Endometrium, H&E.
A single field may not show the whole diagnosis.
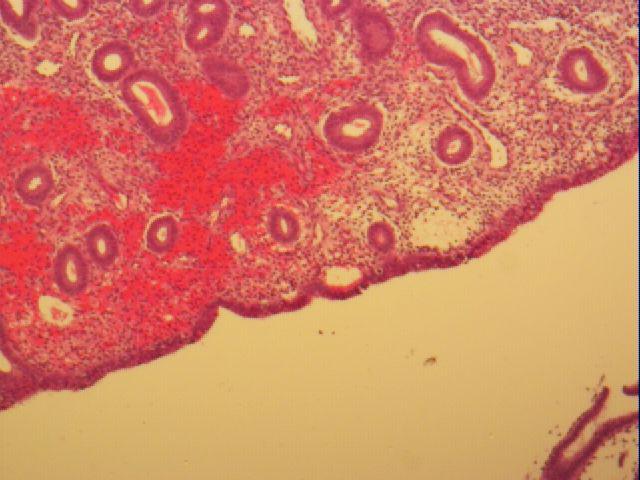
Appearances are of normal proliferative endometrium.